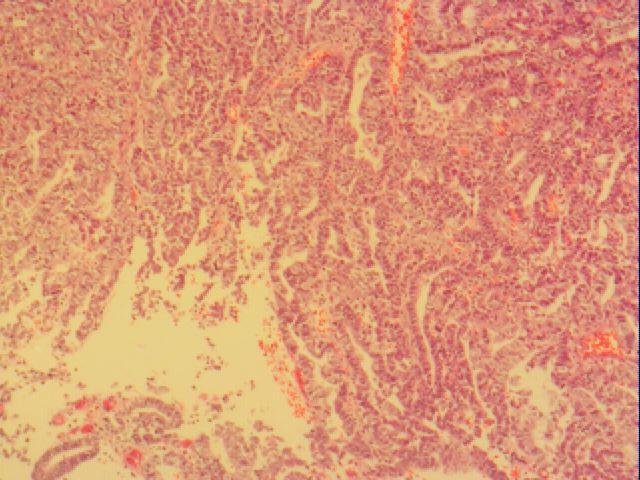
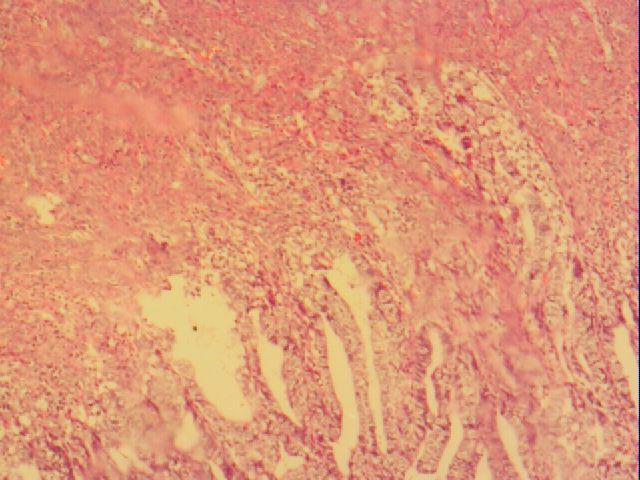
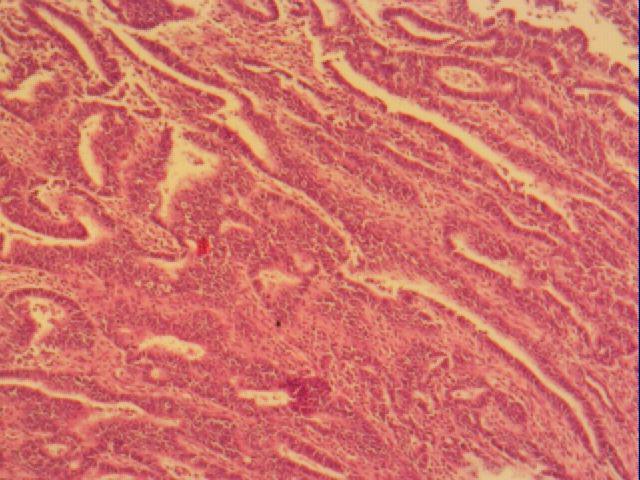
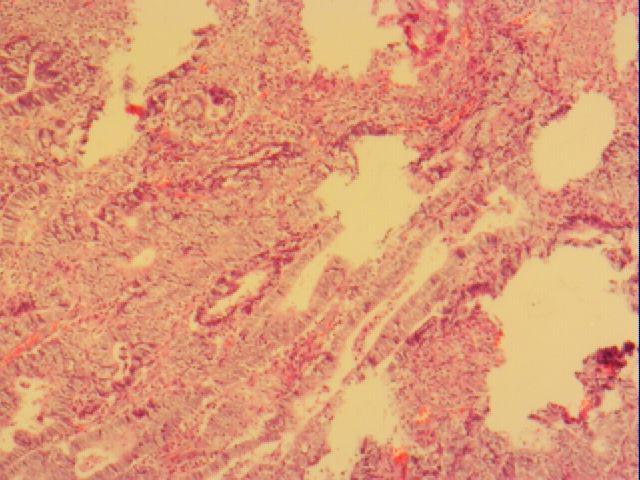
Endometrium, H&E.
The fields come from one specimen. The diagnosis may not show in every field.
Diagnosis: endometrial adenocarcinoma.